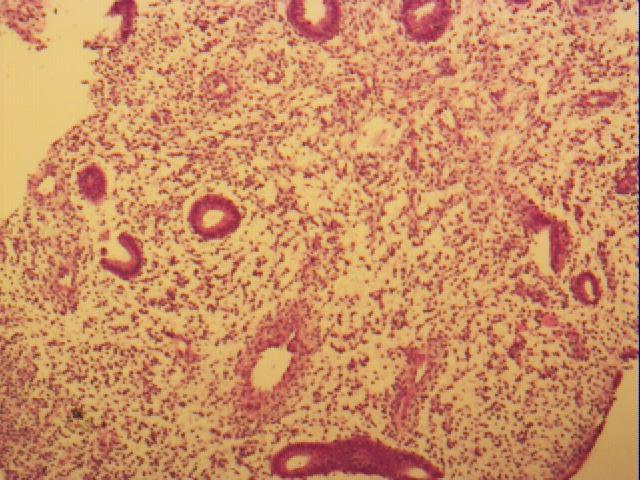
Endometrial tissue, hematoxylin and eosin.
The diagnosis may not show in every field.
The findings are those of normal endometrium, proliferative (follicular) phase.